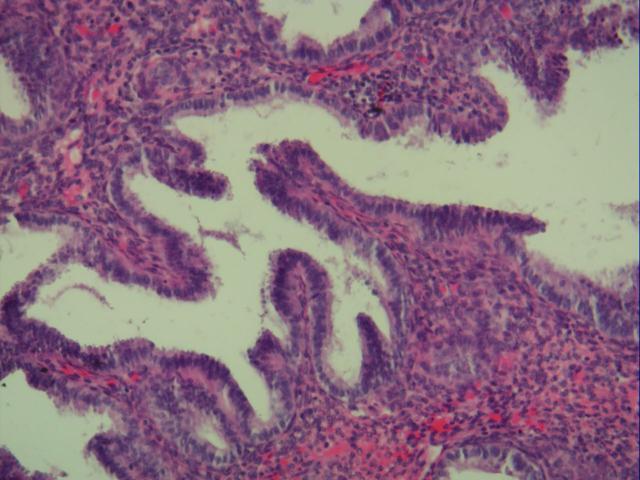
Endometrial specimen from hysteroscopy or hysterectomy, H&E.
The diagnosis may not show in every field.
Impression: normal secretory endometrium.